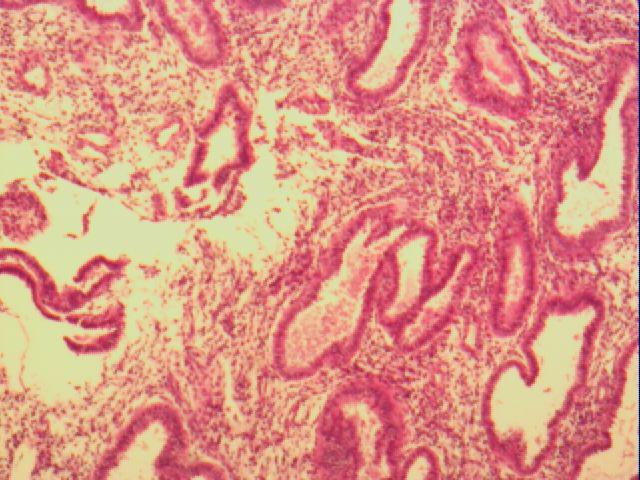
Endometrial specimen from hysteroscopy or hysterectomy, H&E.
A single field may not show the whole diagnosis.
Impression: secretory-phase endometrium.